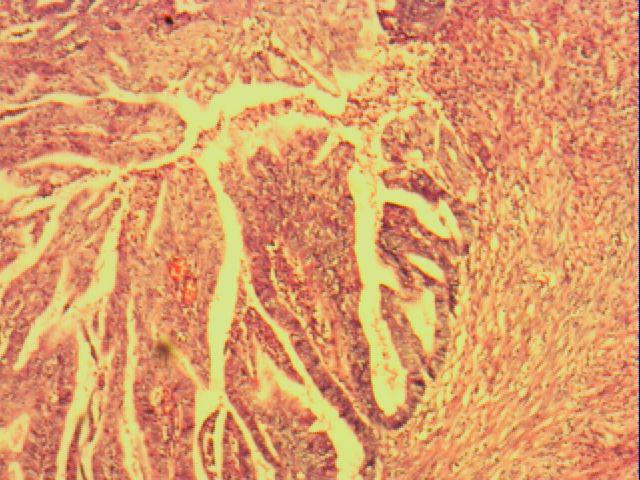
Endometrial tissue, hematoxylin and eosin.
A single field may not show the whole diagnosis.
Appearances are of adenocarcinoma of the endometrium.